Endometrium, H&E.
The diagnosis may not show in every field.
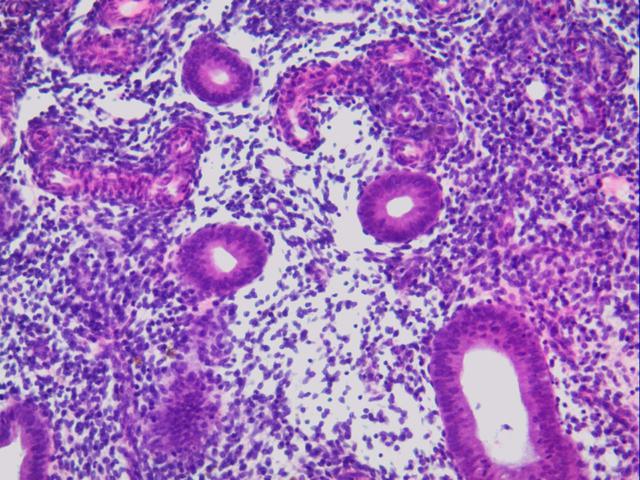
Diagnosis: endometrial polyp.